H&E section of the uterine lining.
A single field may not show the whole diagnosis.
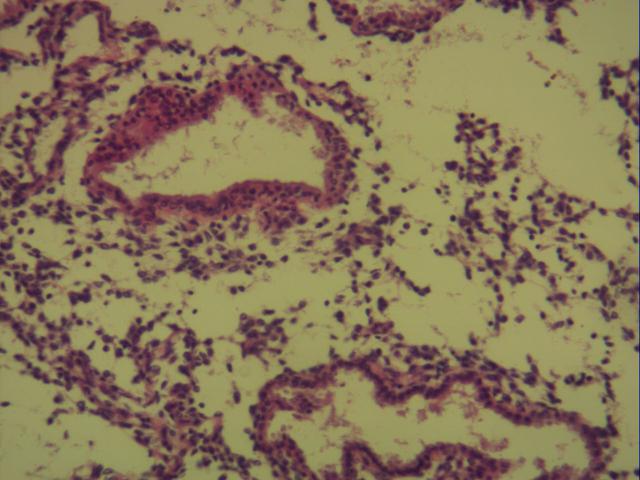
Diagnosis: normal secretory endometrium.